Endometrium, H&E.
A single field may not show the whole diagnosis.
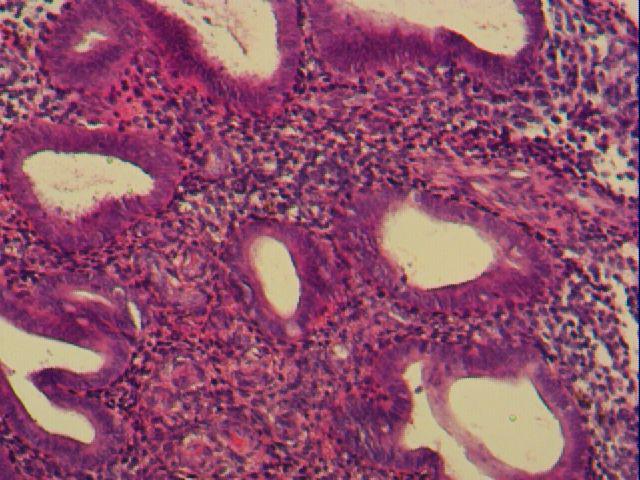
The tissue shows proliferative-phase endometrium.